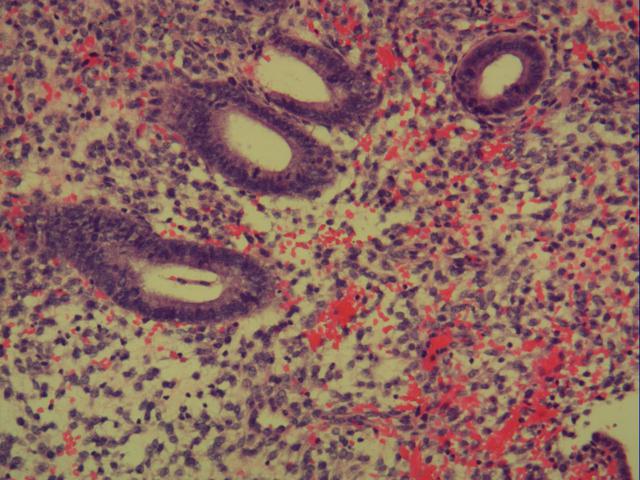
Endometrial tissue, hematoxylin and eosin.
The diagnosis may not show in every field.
Diagnosis: proliferative-phase endometrium.